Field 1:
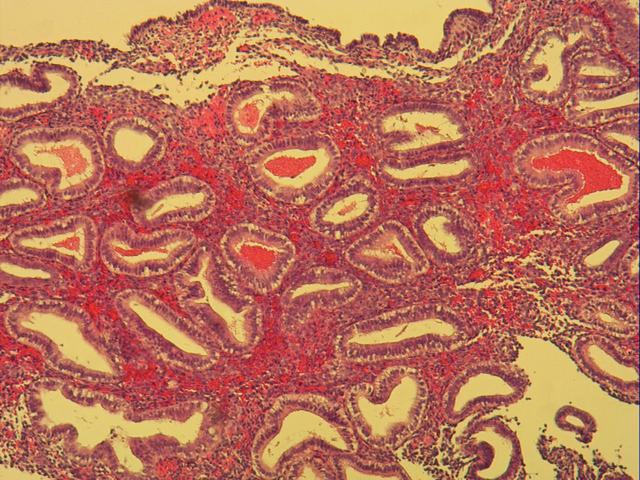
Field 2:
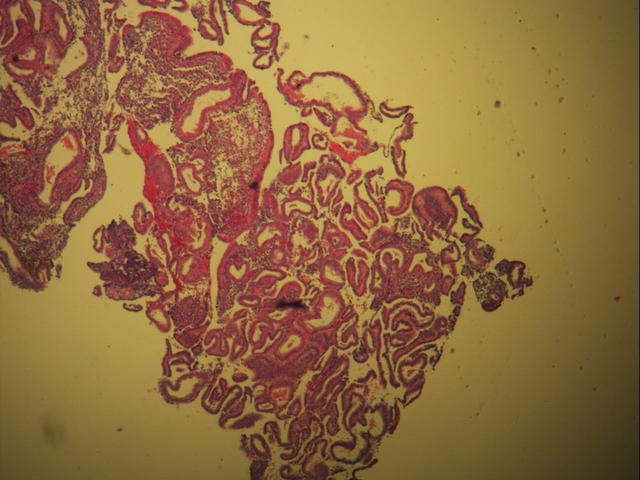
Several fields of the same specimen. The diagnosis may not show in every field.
Endometrial tissue, hematoxylin and eosin.
Impression: normal endometrium, secretory (luteal) phase.